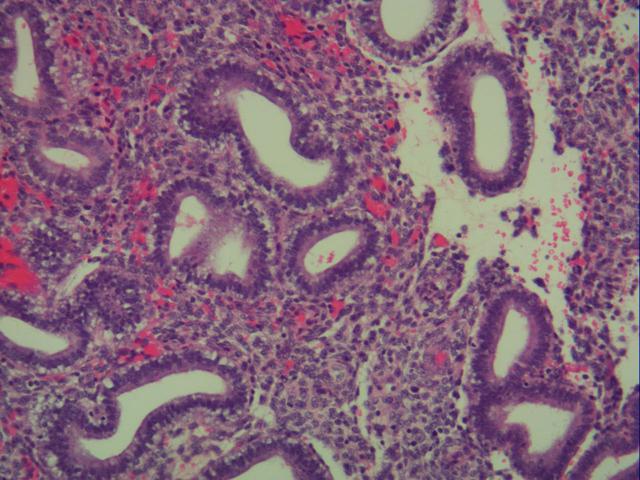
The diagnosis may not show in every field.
Endometrium, H&E.
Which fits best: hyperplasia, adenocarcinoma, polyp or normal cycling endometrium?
Normal cycling endometrium.
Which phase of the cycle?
Secretory.